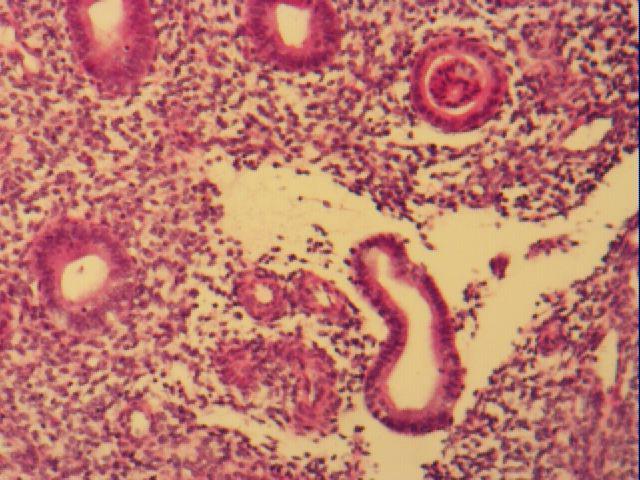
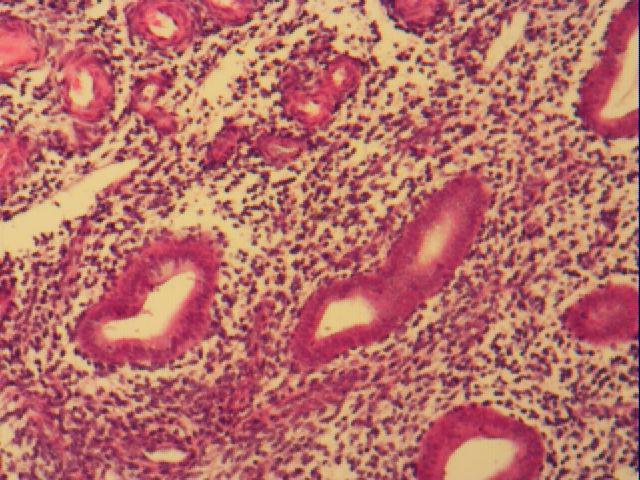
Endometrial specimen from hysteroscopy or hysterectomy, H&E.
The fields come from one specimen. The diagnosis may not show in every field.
The tissue shows an endometrial polyp.